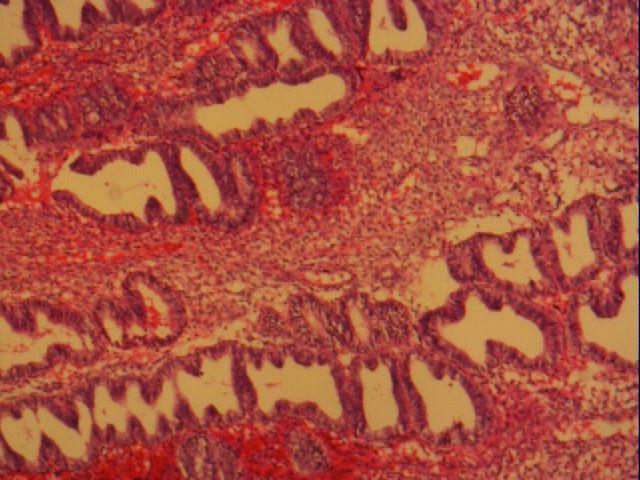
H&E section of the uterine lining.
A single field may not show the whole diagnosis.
Appearances are of normal endometrium, secretory (luteal) phase.